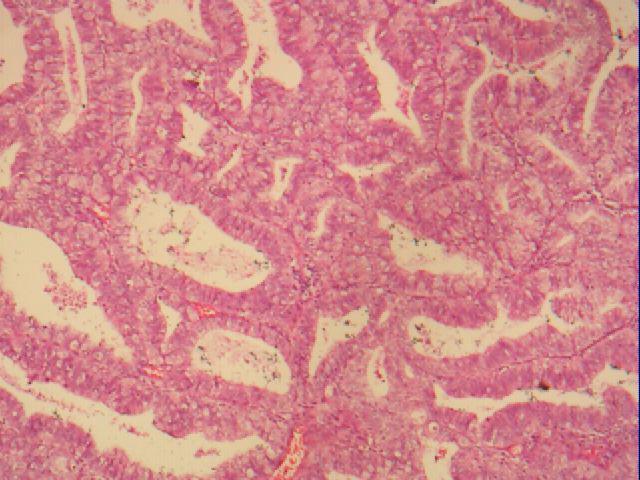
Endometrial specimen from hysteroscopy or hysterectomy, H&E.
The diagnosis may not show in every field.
Diagnosis: normal secretory endometrium.